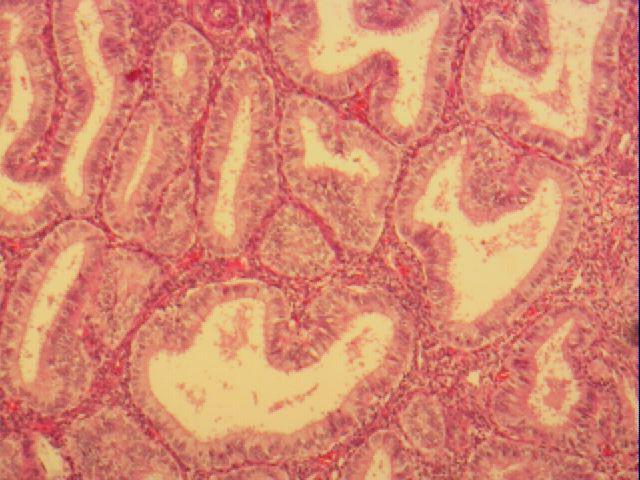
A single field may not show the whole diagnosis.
Endometrium, H&E.
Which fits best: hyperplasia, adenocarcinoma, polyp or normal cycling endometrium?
Normal cycling endometrium.
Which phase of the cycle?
Secretory.